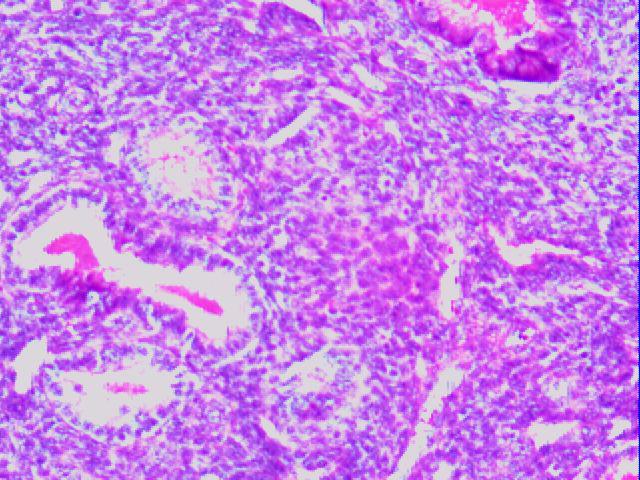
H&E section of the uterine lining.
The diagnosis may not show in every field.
Diagnosis: secretory-phase endometrium.